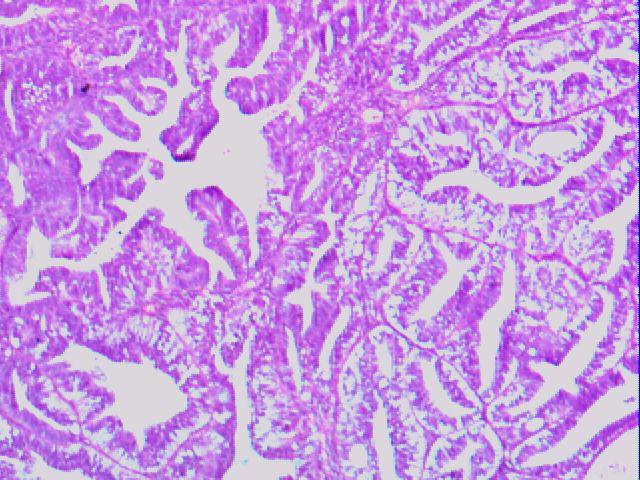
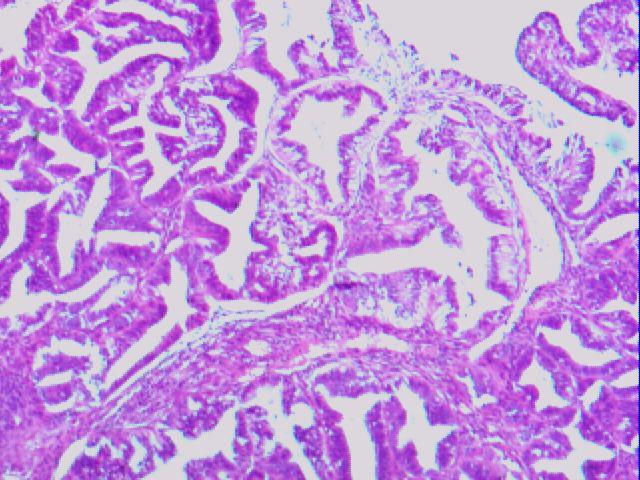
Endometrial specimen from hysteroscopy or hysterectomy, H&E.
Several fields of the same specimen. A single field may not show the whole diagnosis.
Diagnosis: adenocarcinoma of the endometrium.